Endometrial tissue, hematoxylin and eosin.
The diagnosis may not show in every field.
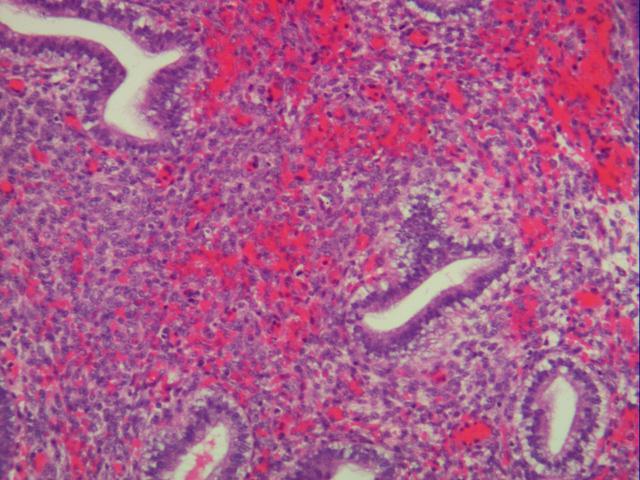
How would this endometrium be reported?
Secretory-phase endometrium.